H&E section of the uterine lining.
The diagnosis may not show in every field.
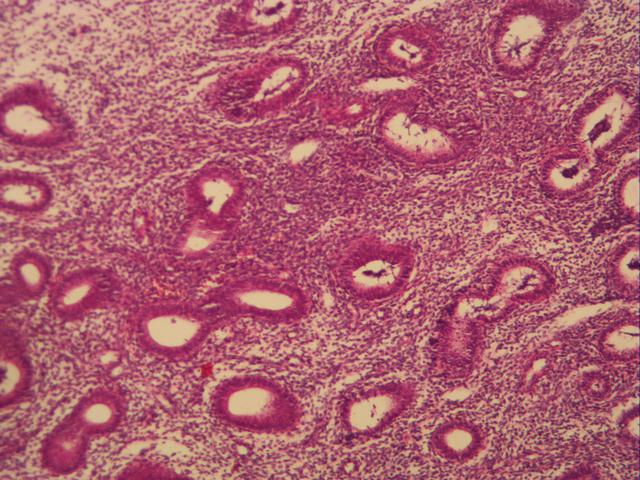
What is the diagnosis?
Proliferative-phase endometrium.